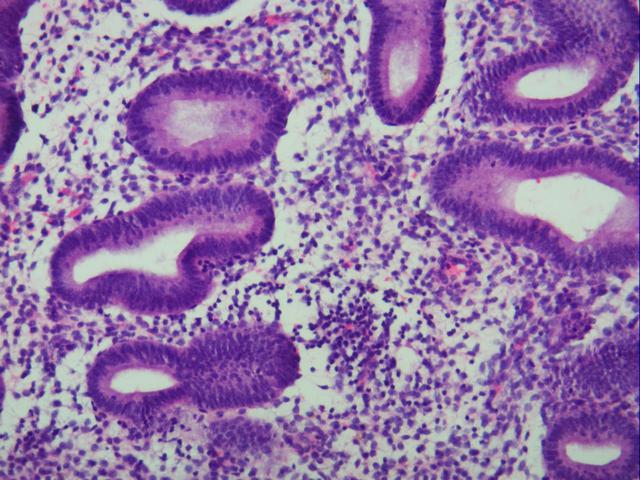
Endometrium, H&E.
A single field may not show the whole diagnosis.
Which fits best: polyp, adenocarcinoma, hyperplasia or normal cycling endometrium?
Normal cycling endometrium.
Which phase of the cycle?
Proliferative.